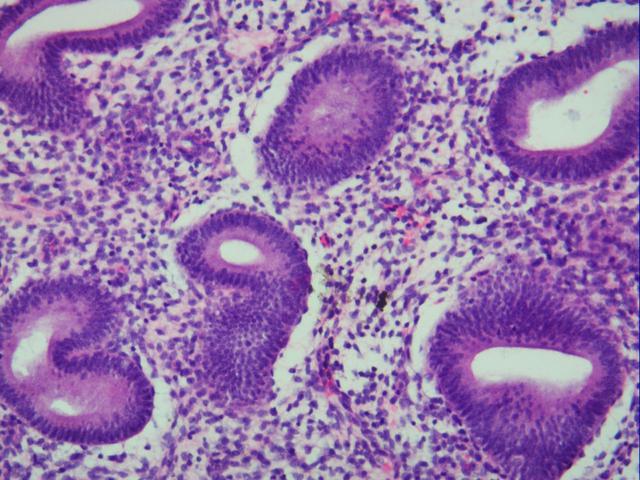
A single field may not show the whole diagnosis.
Endometrial tissue, hematoxylin and eosin.
Impression: normal endometrium, proliferative (follicular) phase.